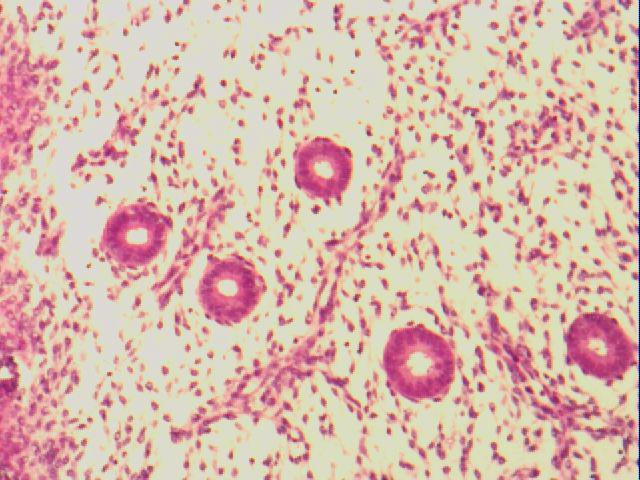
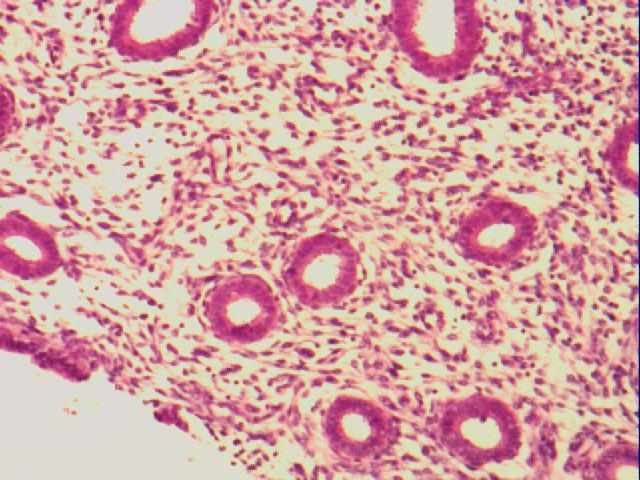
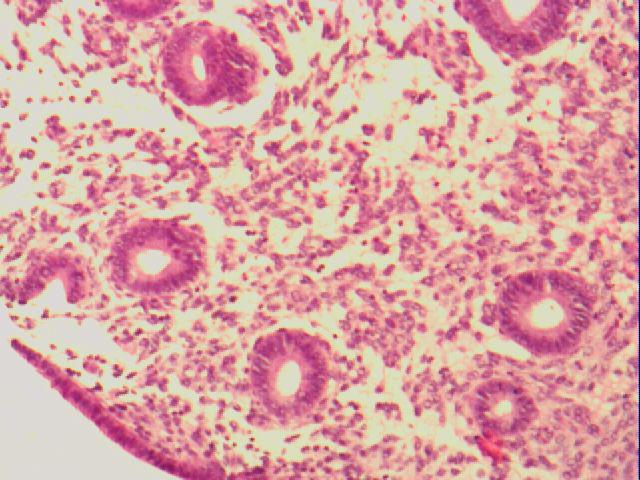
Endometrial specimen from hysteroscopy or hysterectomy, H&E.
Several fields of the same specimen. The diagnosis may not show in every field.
Impression: normal endometrium, proliferative (follicular) phase.